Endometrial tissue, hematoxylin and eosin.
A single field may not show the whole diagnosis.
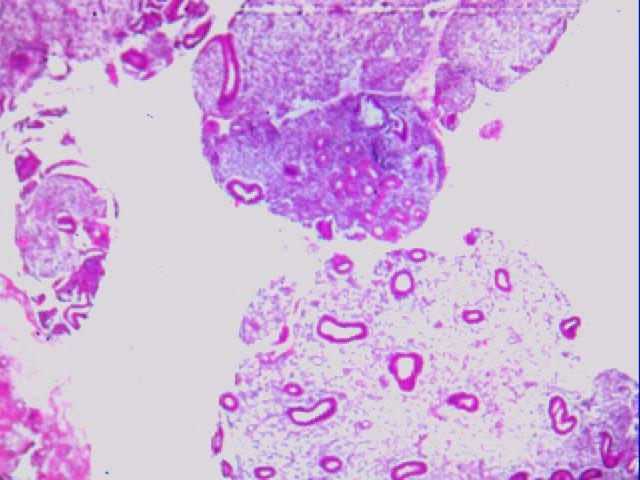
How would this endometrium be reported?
Endometrial polyp.